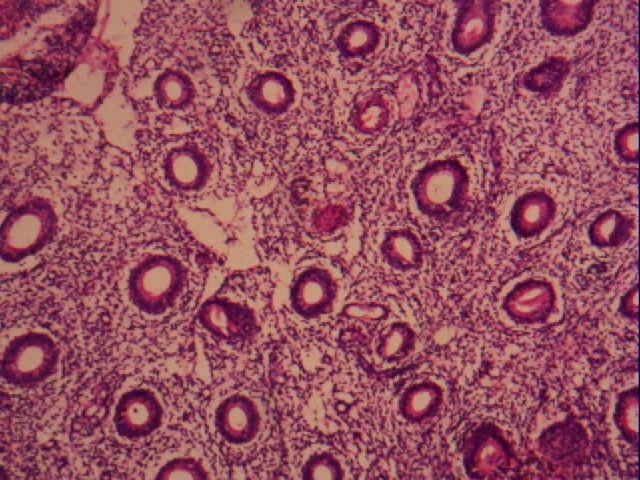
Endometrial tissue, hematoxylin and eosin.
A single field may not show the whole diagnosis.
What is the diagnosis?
Proliferative-phase endometrium.